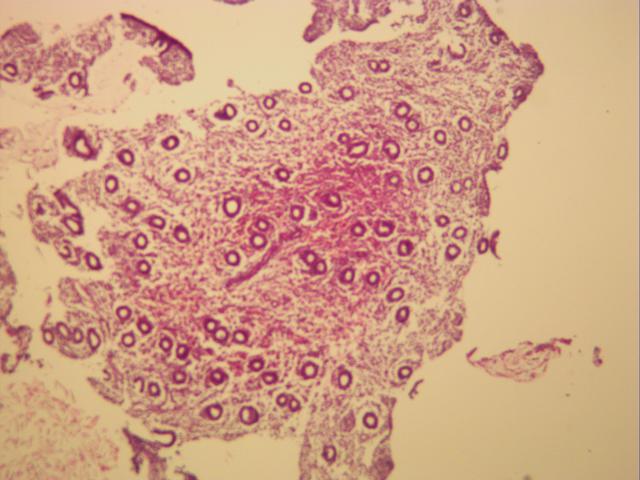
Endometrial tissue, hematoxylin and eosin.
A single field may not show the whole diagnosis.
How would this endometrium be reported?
Normal proliferative endometrium.